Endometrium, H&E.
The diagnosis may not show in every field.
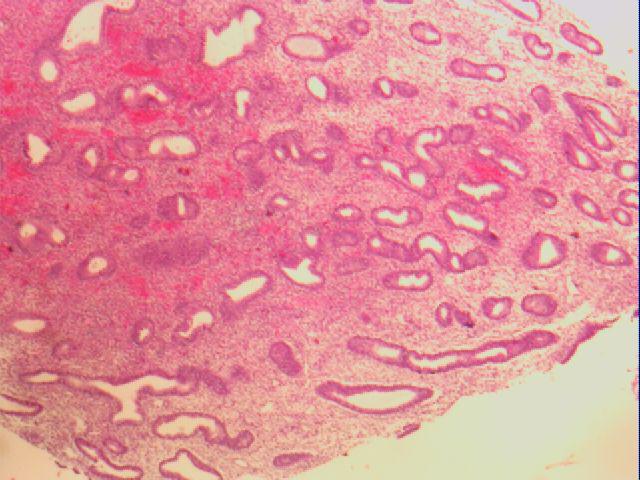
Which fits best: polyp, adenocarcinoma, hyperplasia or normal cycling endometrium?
Polyp.